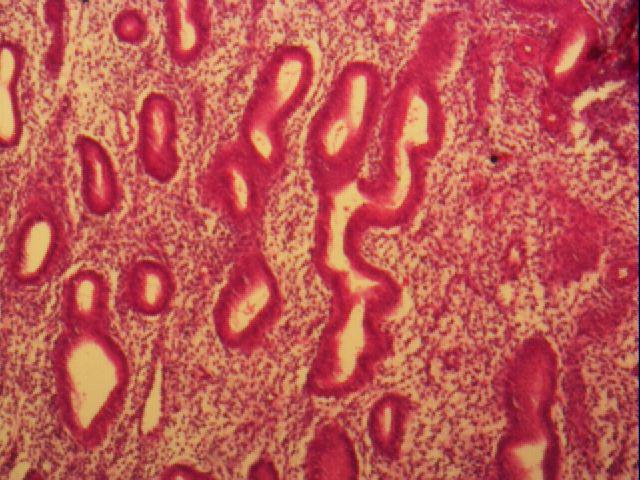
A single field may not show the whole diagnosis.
Endometrial specimen from hysteroscopy or hysterectomy, H&E.
Impression: proliferative-phase endometrium.